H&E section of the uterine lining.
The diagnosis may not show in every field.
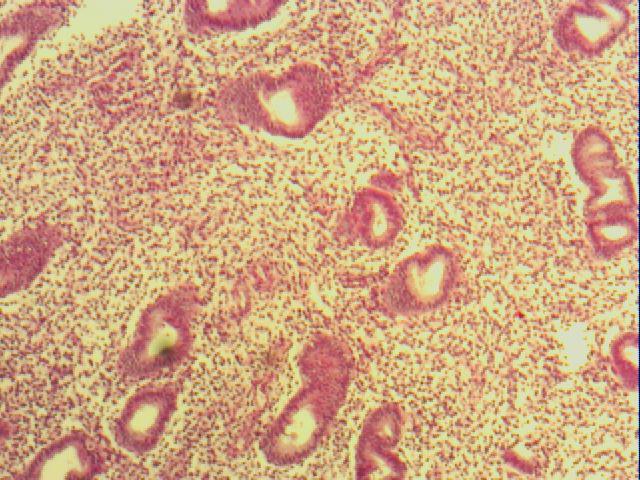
The tissue shows normal endometrium, proliferative (follicular) phase.